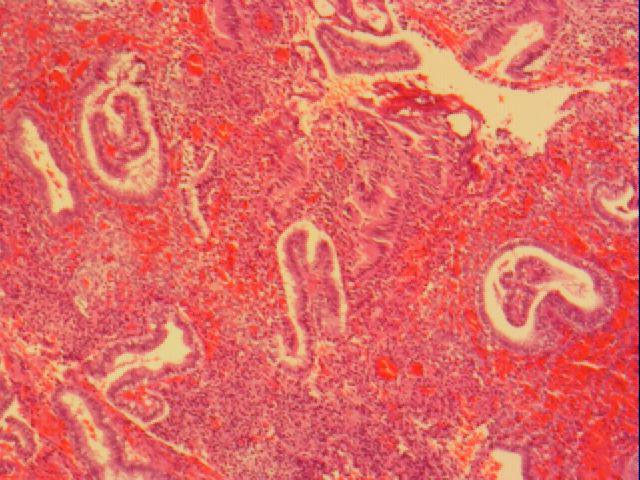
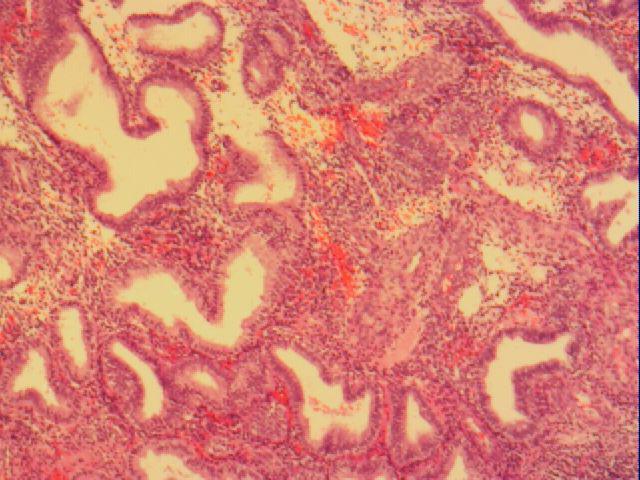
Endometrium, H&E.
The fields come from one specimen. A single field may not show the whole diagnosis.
The tissue shows an endometrial polyp.